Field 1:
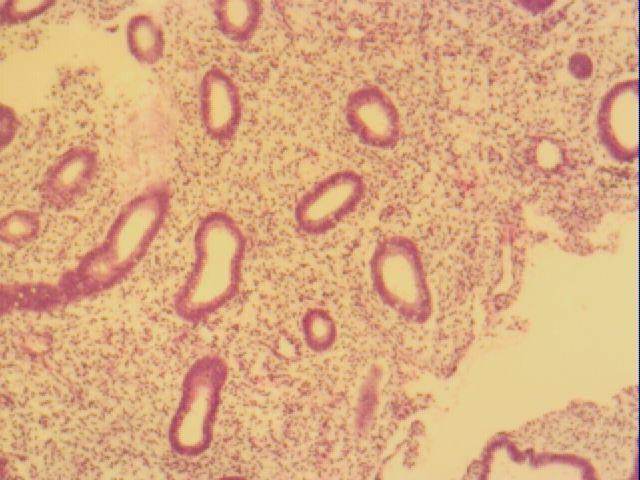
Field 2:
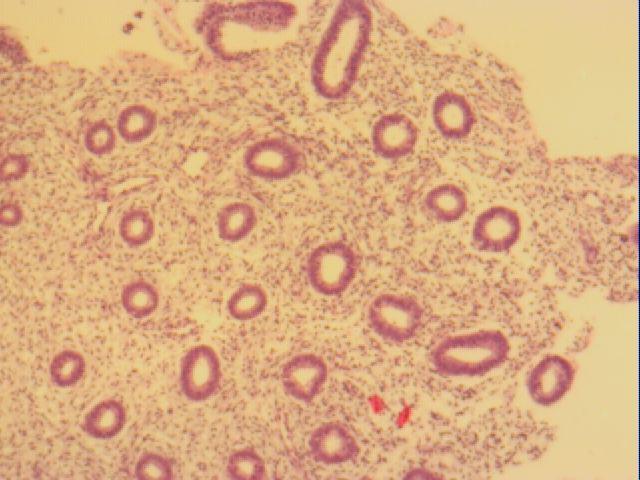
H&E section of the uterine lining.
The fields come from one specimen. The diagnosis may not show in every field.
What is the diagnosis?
Normal proliferative endometrium.